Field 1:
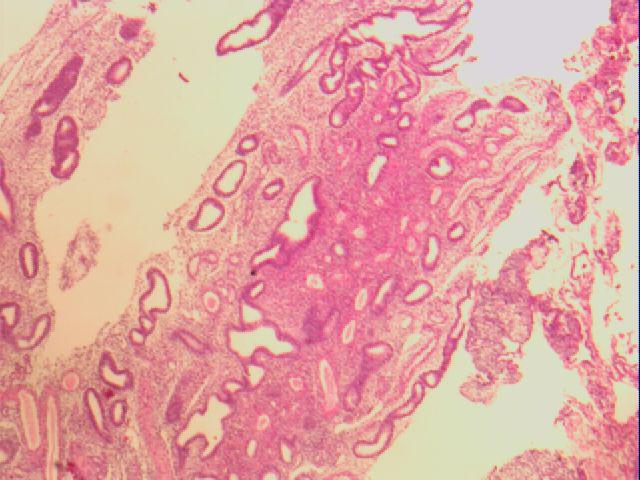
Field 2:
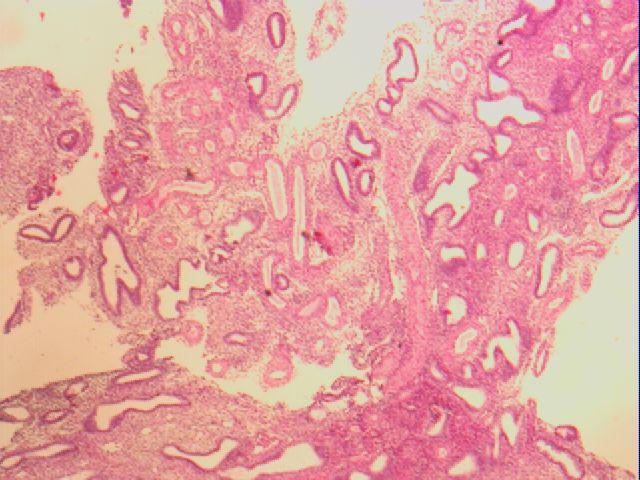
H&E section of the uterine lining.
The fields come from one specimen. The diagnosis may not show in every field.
Impression: endometrial polyp.